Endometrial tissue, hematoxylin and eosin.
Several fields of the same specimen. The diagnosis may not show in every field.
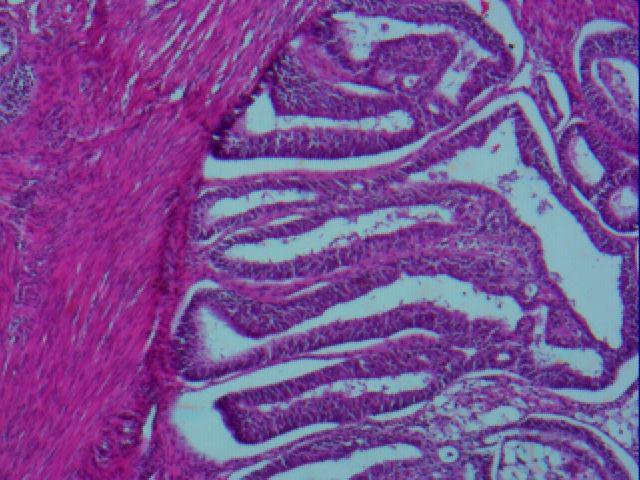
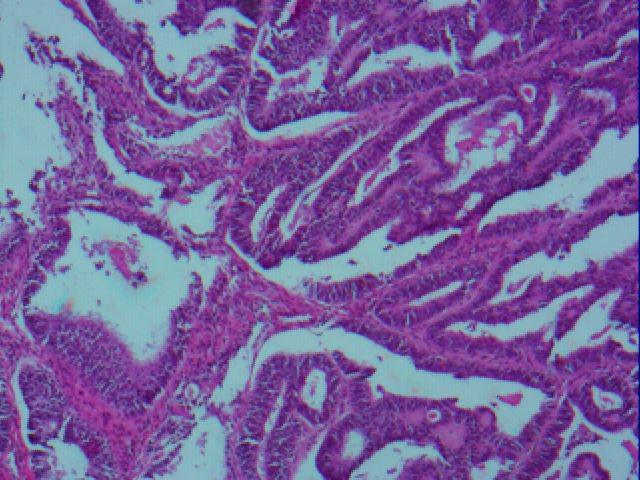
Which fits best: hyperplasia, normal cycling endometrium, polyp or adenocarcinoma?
Adenocarcinoma.